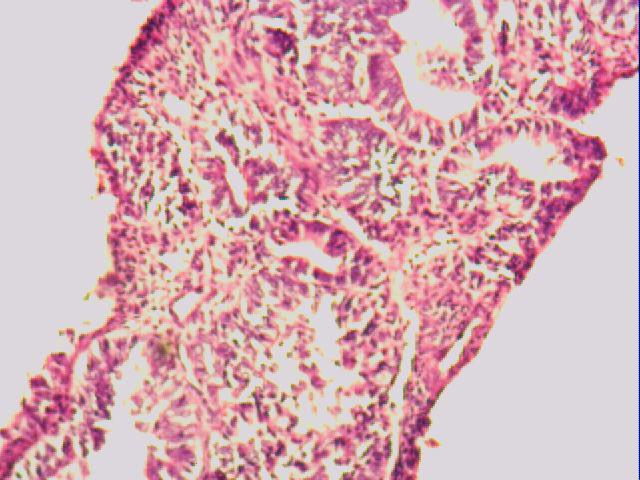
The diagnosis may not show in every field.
Endometrial specimen from hysteroscopy or hysterectomy, H&E.
Impression: endometrial hyperplasia, complex pattern.